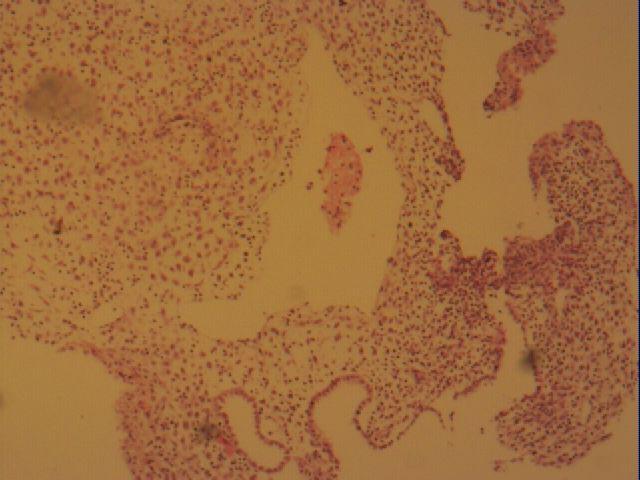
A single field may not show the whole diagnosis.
Endometrial tissue, hematoxylin and eosin.
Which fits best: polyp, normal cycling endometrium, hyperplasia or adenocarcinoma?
Normal cycling endometrium.
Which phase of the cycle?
Secretory.